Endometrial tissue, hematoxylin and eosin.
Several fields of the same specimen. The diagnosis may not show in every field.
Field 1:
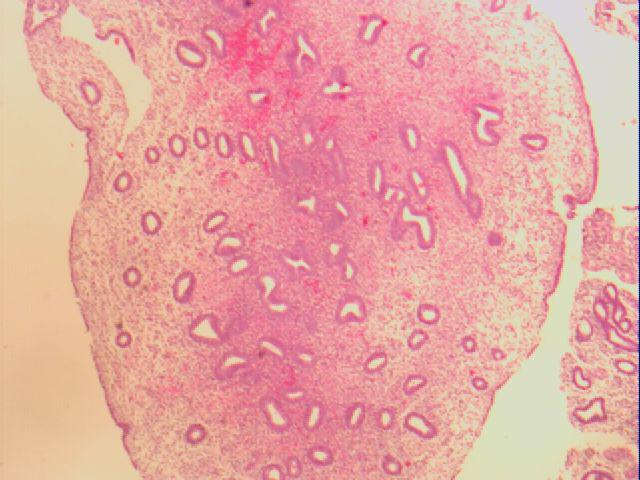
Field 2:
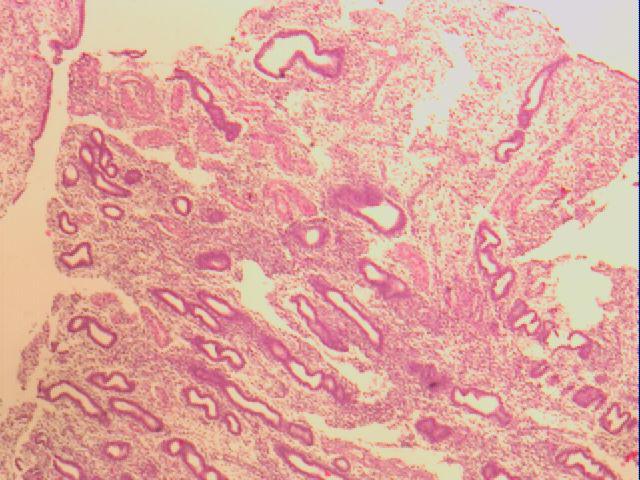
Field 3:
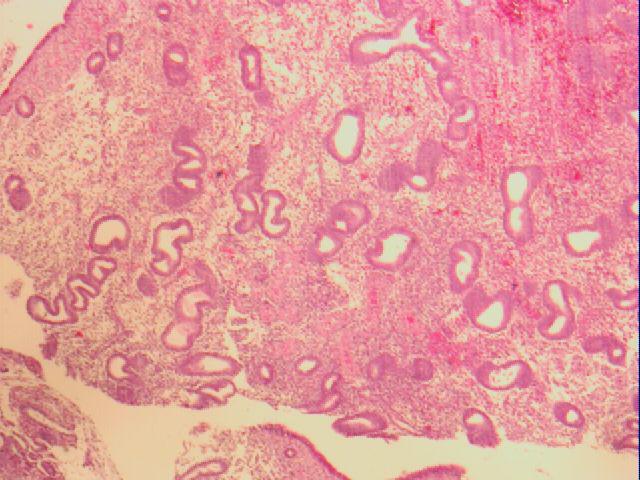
The tissue shows a benign endometrial polyp.